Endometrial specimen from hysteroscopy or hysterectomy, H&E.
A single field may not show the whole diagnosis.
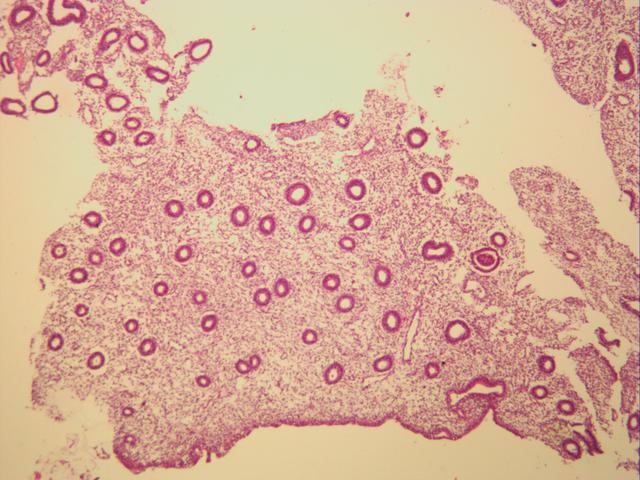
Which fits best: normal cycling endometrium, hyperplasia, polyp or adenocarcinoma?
Normal cycling endometrium.
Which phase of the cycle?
Proliferative.